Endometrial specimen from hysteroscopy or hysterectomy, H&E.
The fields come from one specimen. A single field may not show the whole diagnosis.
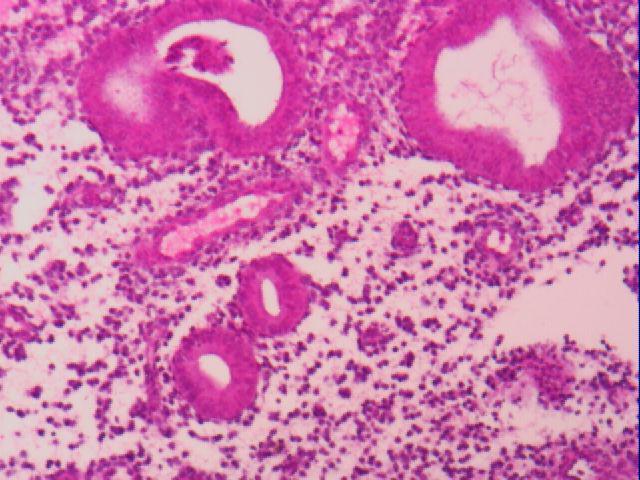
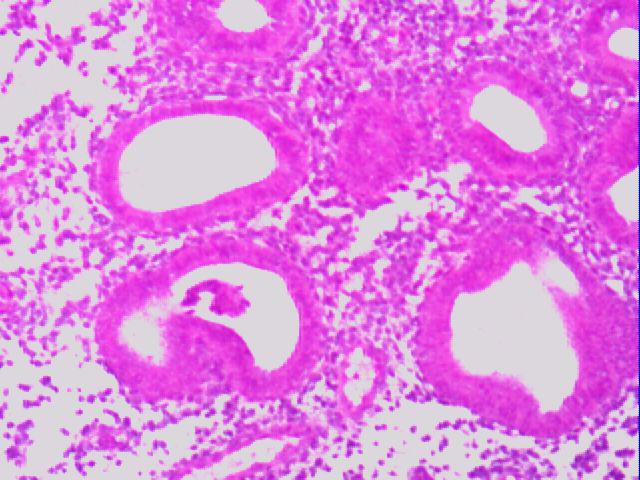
Impression: normal endometrium, proliferative (follicular) phase.